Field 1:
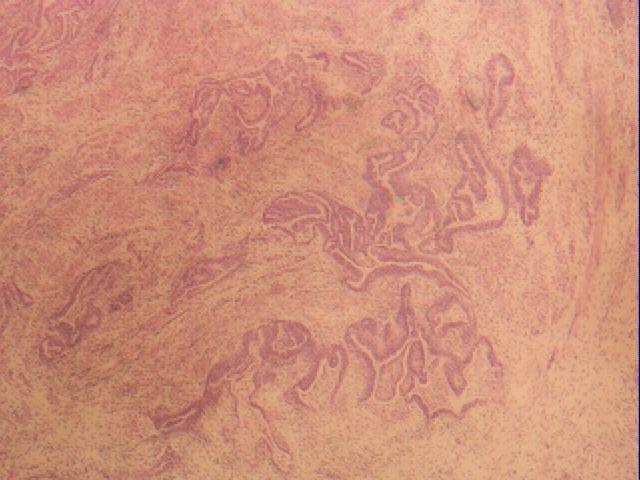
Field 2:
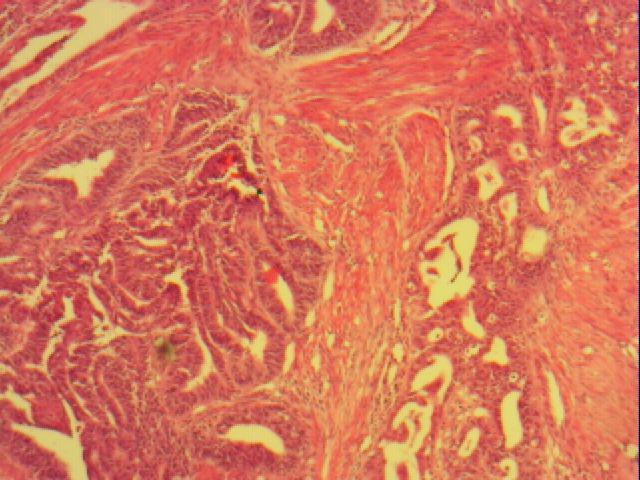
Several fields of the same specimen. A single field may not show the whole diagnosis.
Endometrium, H&E.
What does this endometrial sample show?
Endometrial adenocarcinoma.